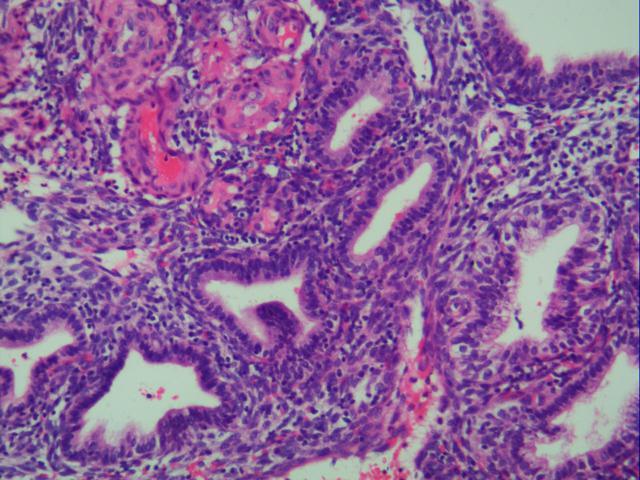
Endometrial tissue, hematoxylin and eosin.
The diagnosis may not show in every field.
Diagnosis: endometrial polyp.